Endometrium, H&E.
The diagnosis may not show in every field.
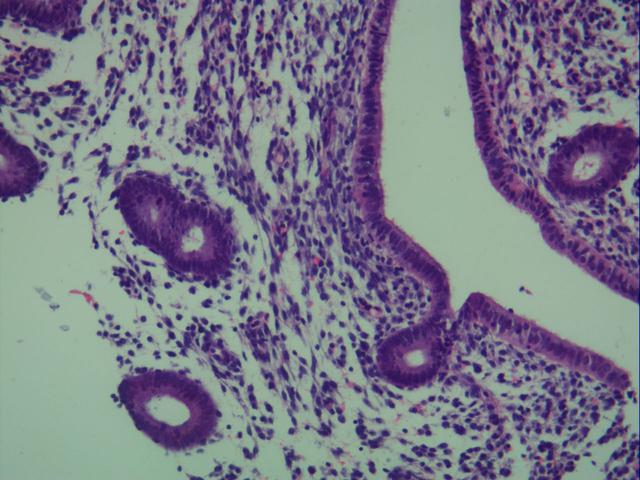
Appearances are of normal proliferative endometrium.